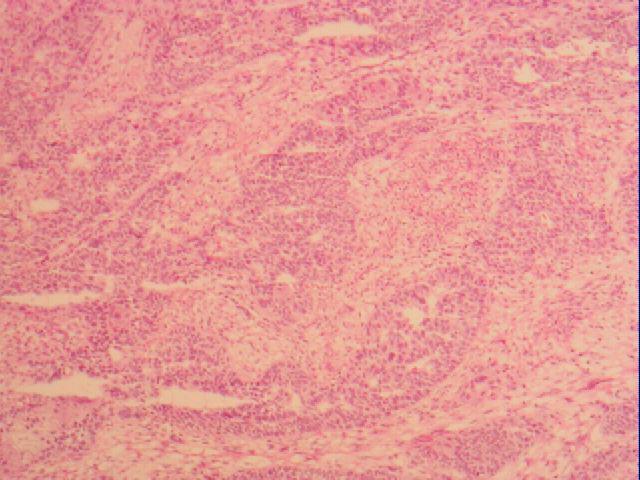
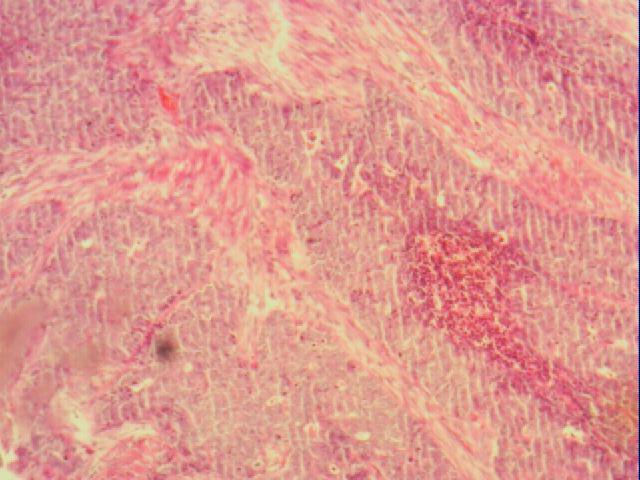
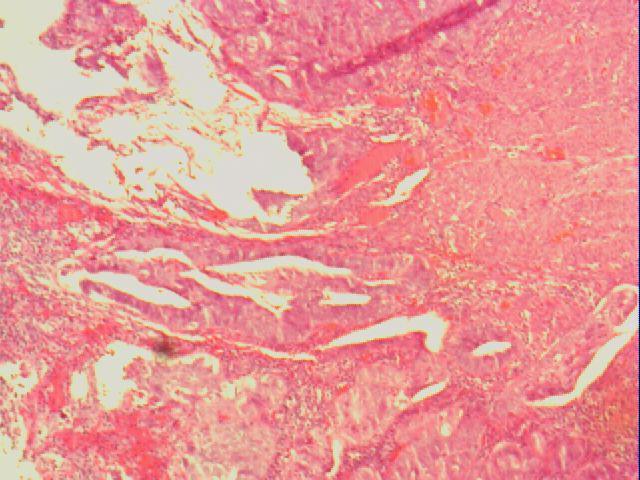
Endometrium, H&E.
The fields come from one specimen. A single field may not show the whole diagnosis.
Impression: endometrial adenocarcinoma.